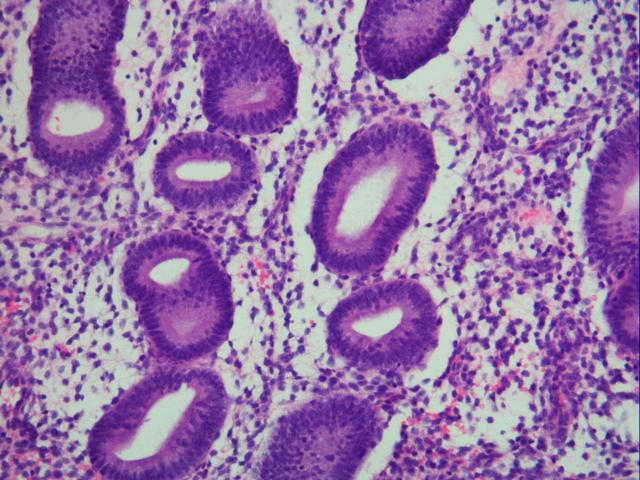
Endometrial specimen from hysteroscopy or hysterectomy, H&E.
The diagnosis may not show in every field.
The findings are those of normal proliferative endometrium.